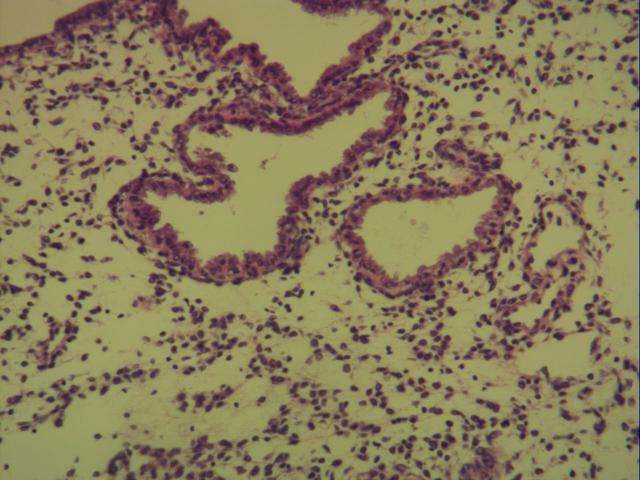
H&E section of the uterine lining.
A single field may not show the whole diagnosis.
Diagnosis: normal endometrium, secretory (luteal) phase.